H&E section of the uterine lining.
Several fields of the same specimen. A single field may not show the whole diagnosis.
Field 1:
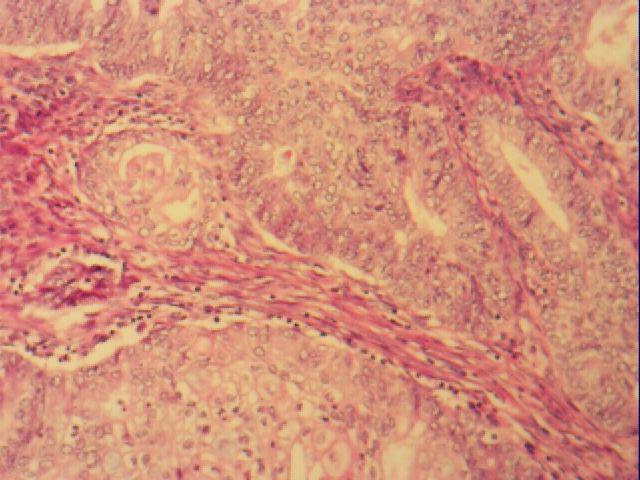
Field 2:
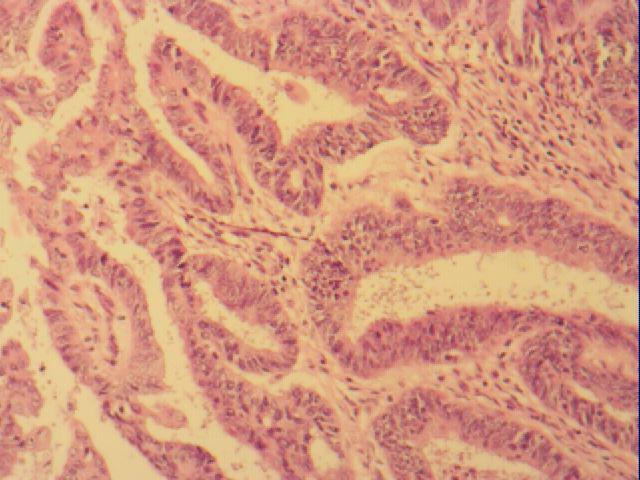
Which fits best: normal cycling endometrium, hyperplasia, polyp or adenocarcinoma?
Adenocarcinoma.